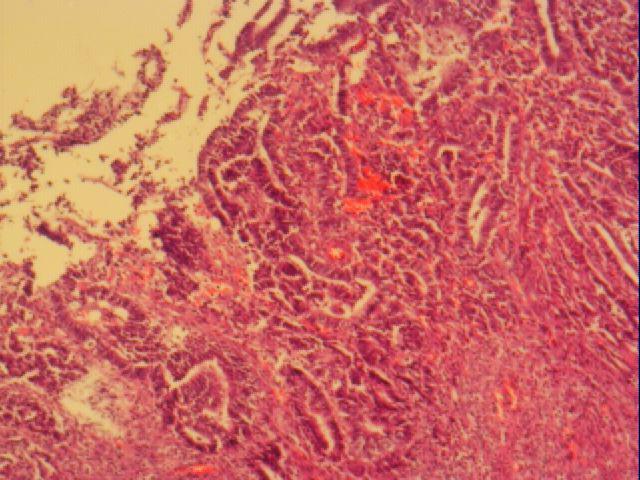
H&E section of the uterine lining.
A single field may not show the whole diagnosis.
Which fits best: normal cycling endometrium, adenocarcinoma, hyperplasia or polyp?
Adenocarcinoma.